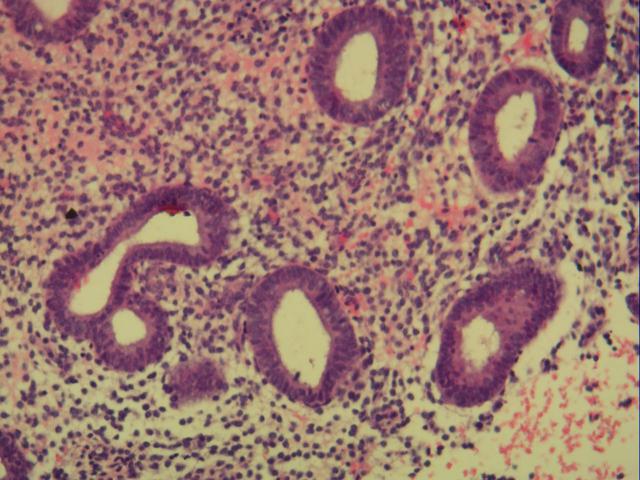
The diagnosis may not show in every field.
Endometrium, H&E.
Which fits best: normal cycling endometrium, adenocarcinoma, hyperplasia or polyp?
Normal cycling endometrium.
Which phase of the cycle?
Proliferative.